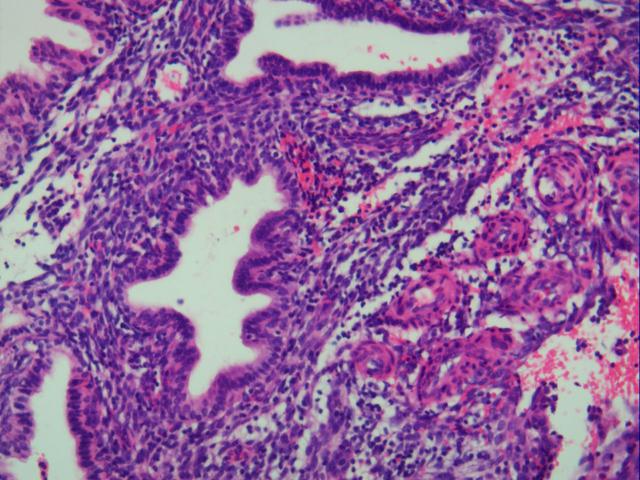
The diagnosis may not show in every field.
H&E section of the uterine lining.
The tissue shows an endometrial polyp.